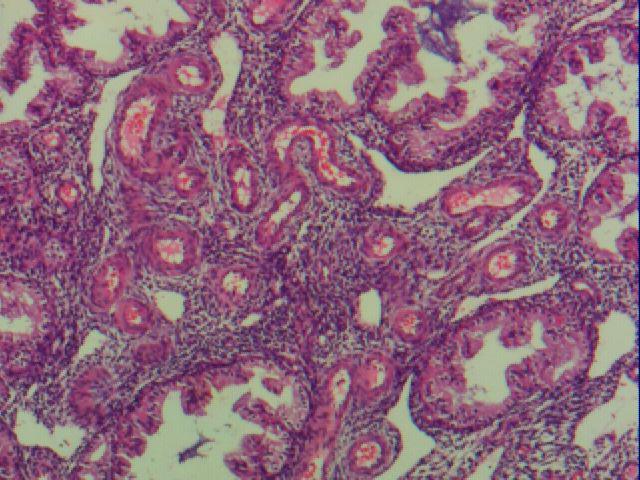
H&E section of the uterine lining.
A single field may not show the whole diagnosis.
Diagnosis: endometrial polyp.